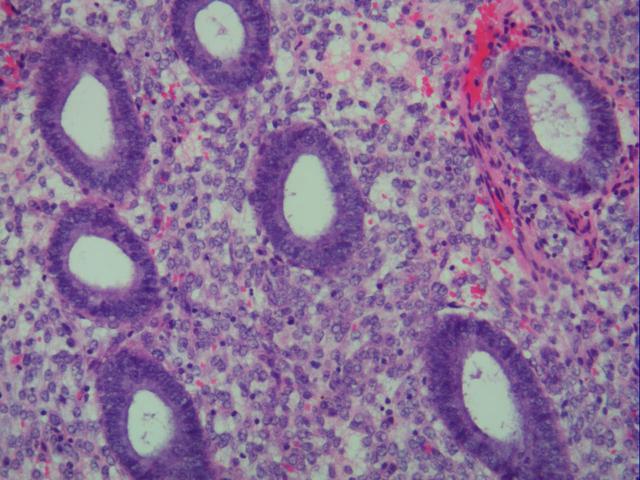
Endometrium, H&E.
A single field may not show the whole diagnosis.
Diagnosis: proliferative-phase endometrium.